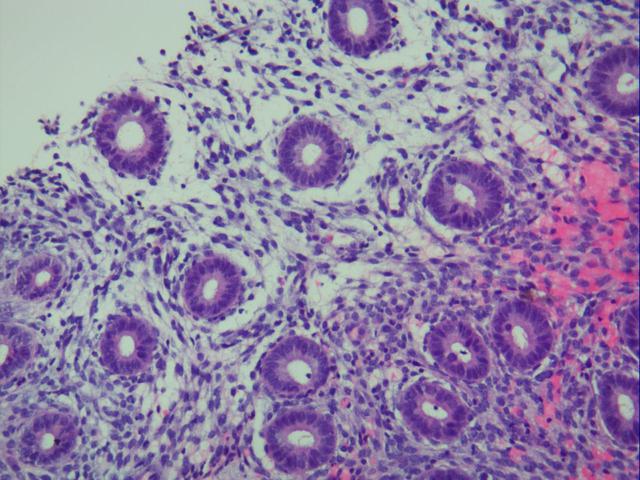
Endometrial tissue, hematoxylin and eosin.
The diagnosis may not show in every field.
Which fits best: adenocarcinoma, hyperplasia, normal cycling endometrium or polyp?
Normal cycling endometrium.
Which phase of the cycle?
Proliferative.